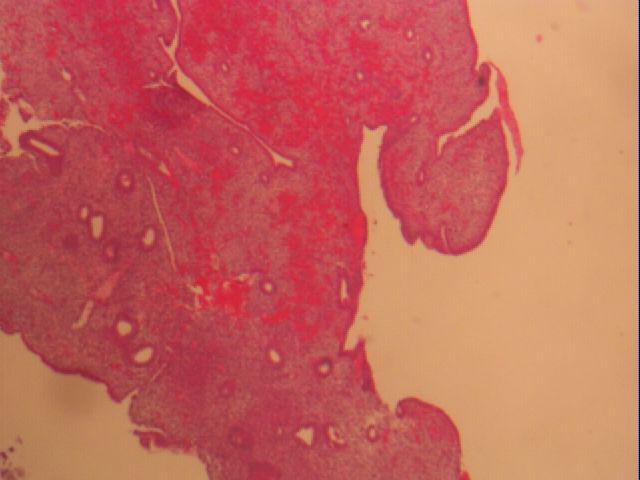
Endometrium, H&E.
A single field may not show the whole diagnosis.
Diagnosis: benign endometrial polyp.